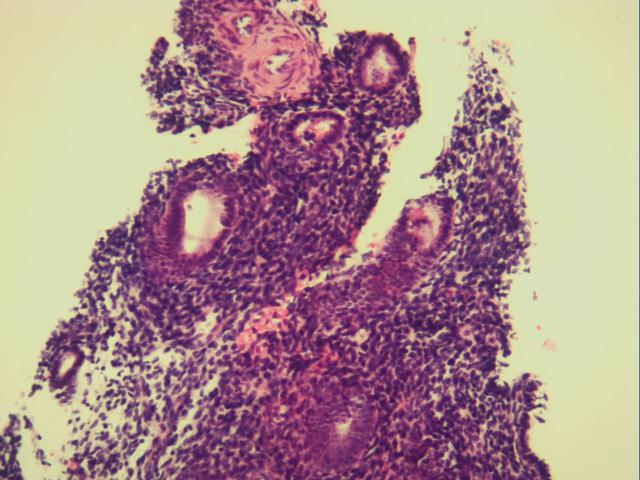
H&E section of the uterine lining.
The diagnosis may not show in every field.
Impression: endometrial polyp.